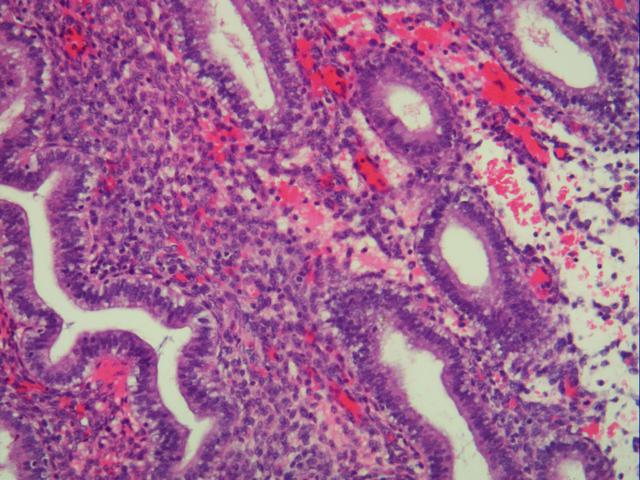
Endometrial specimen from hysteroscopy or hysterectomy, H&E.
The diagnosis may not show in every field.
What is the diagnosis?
Secretory-phase endometrium.